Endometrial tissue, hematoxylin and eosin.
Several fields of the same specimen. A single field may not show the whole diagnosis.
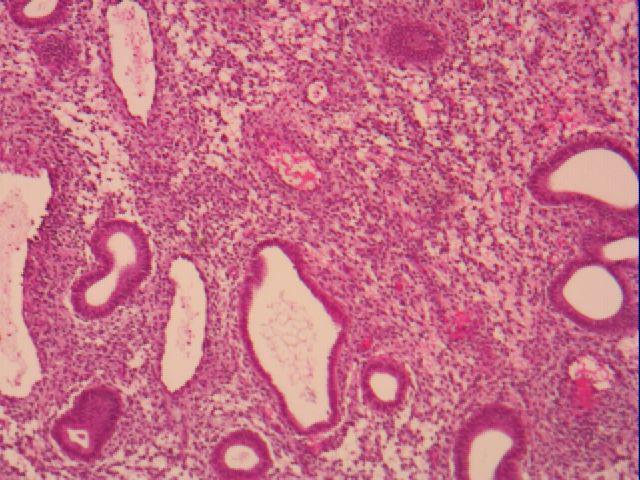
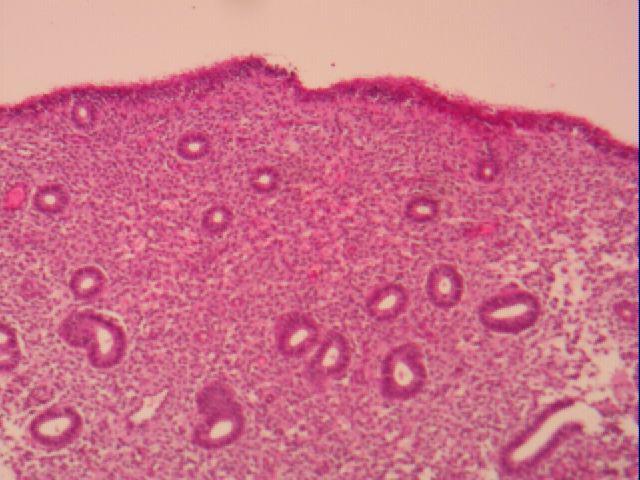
Impression: endometrial polyp.